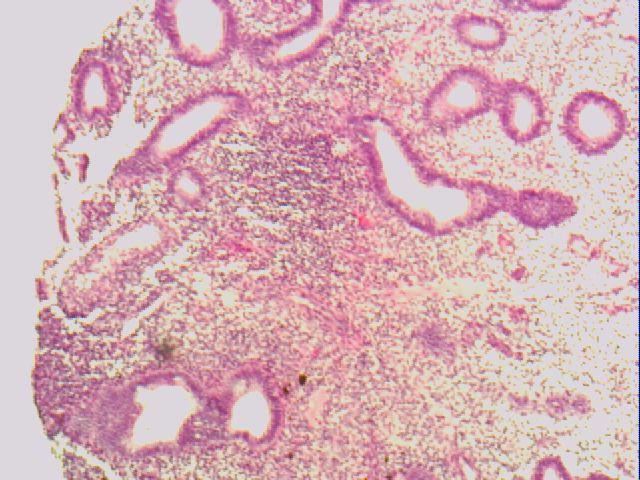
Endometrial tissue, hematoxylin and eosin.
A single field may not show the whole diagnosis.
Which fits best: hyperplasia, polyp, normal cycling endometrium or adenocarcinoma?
Normal cycling endometrium.
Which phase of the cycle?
Proliferative.